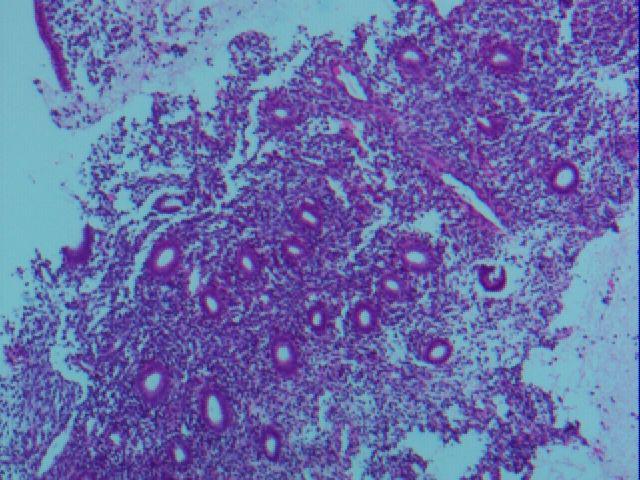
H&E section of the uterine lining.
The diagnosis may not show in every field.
Appearances are of an endometrial polyp.